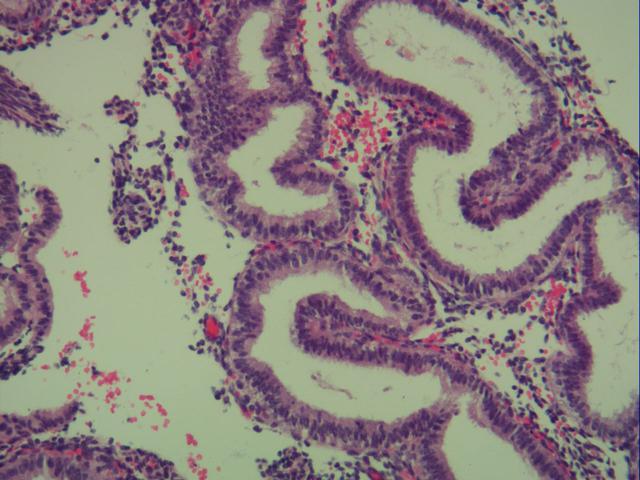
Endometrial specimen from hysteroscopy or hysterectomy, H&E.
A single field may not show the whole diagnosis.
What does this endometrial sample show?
Normal endometrium, secretory (luteal) phase.